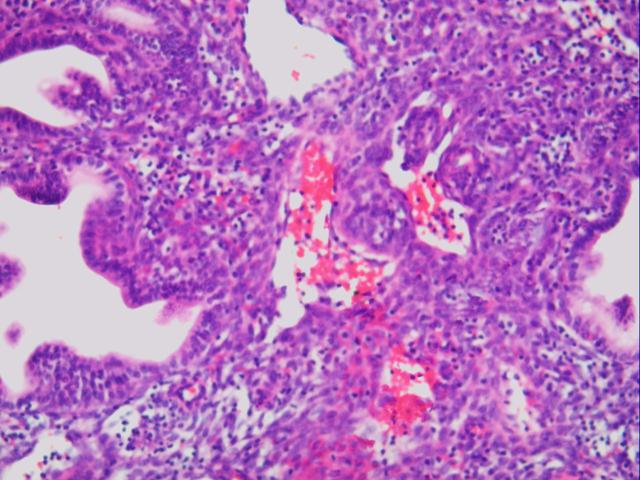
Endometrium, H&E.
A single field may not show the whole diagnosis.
Diagnosis: endometrial polyp.